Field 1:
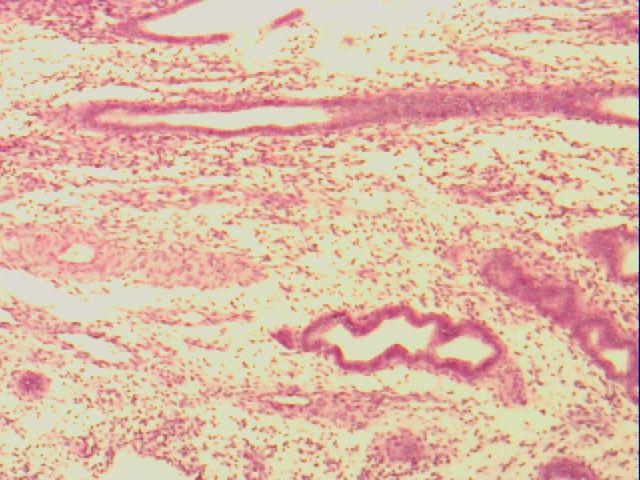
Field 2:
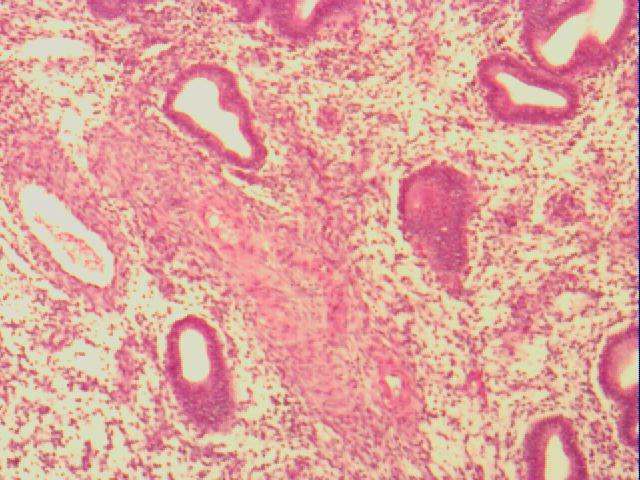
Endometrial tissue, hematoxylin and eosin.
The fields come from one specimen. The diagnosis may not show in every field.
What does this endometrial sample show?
Benign endometrial polyp.